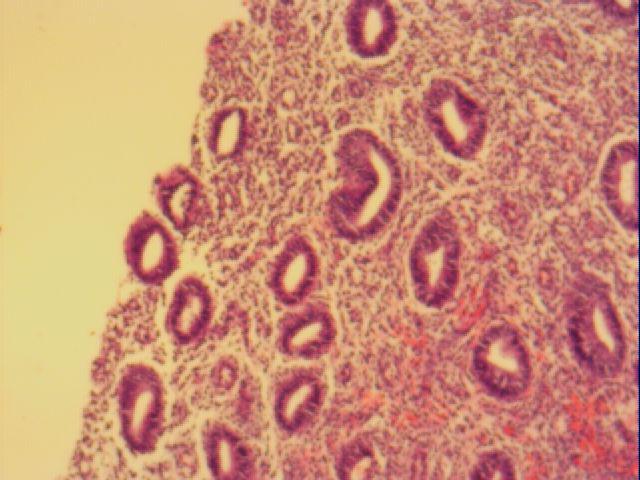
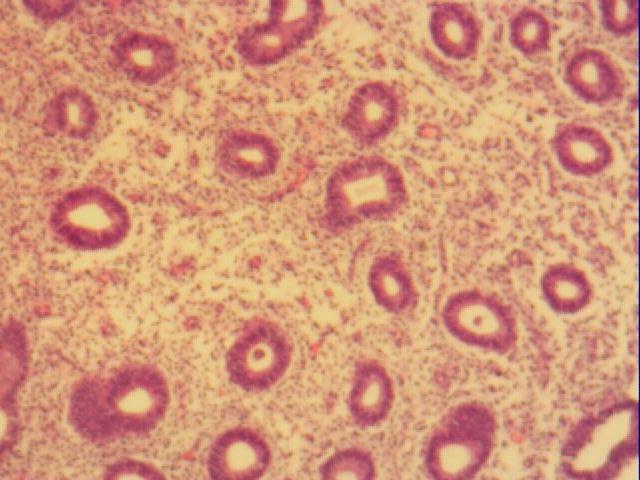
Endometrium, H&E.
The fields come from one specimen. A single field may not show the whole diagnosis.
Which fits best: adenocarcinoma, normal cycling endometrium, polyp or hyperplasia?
Normal cycling endometrium.
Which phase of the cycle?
Proliferative.